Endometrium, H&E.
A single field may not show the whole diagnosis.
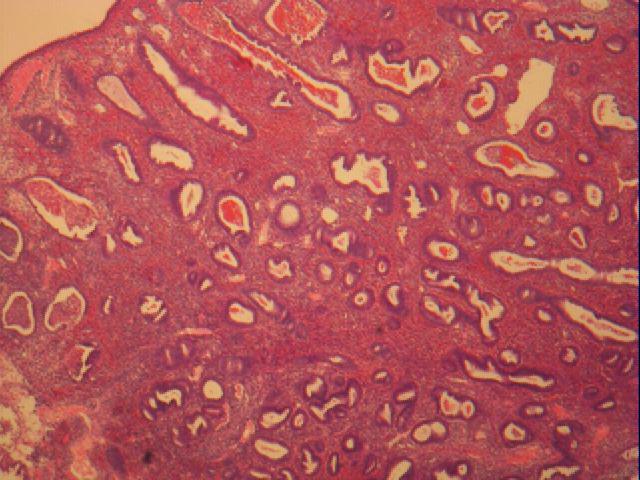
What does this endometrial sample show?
Complex endometrial hyperplasia.